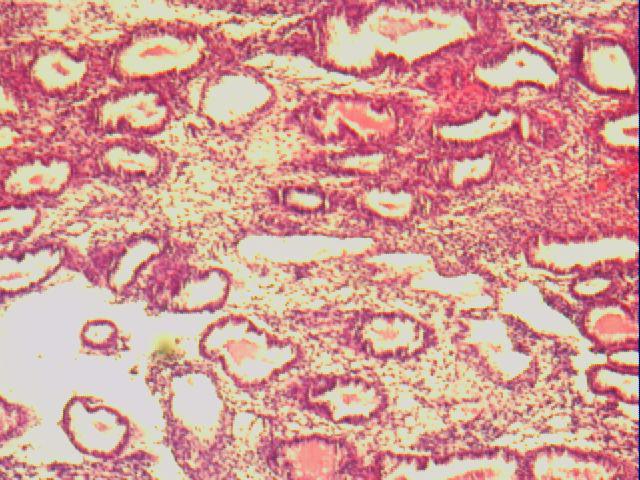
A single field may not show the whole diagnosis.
Endometrial specimen from hysteroscopy or hysterectomy, H&E.
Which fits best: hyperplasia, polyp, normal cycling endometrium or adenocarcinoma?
Normal cycling endometrium.
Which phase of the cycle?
Secretory.